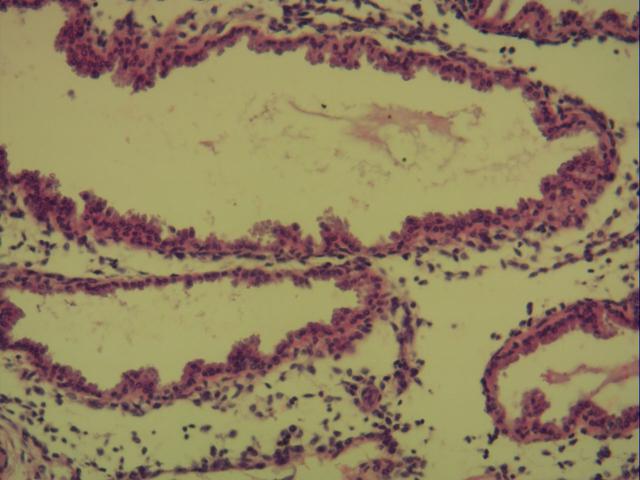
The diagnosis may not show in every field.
Endometrial specimen from hysteroscopy or hysterectomy, H&E.
Appearances are of secretory-phase endometrium.